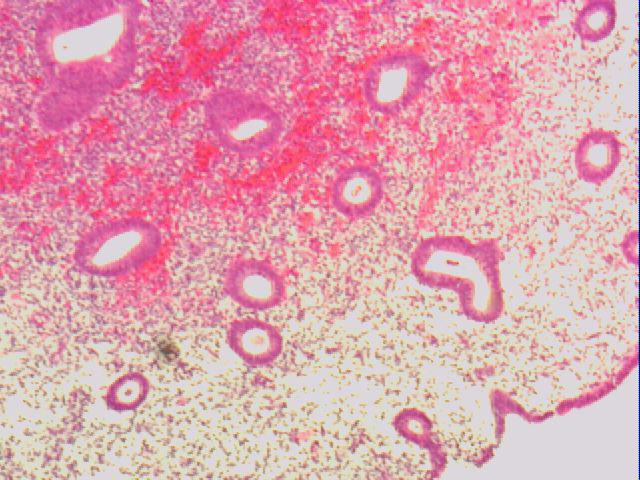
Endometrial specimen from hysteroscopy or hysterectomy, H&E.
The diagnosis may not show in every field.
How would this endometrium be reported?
Normal proliferative endometrium.